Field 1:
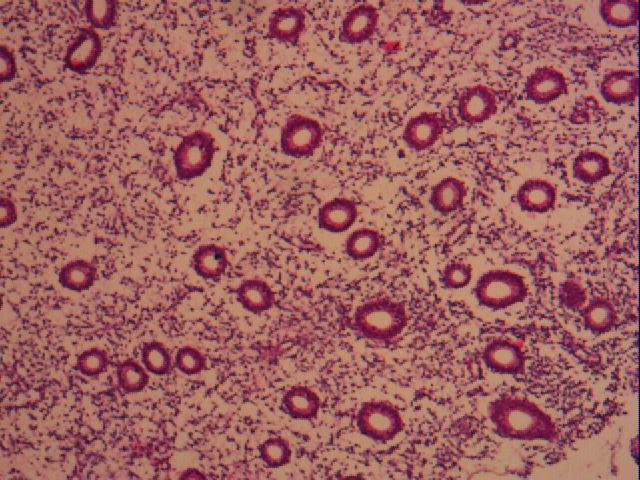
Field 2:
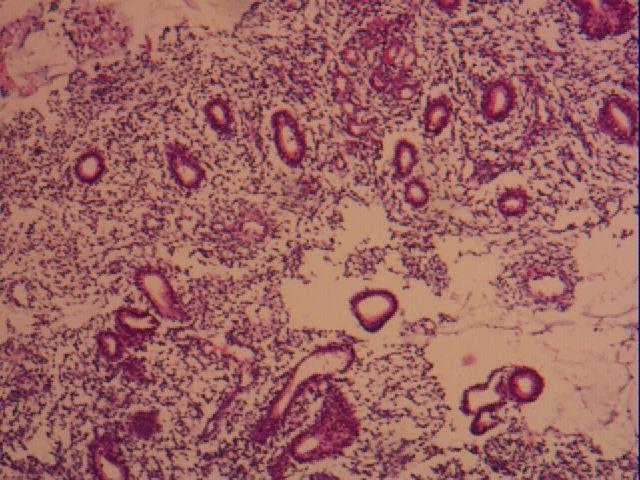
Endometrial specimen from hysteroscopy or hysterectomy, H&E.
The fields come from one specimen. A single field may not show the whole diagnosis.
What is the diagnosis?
Normal endometrium, proliferative (follicular) phase.